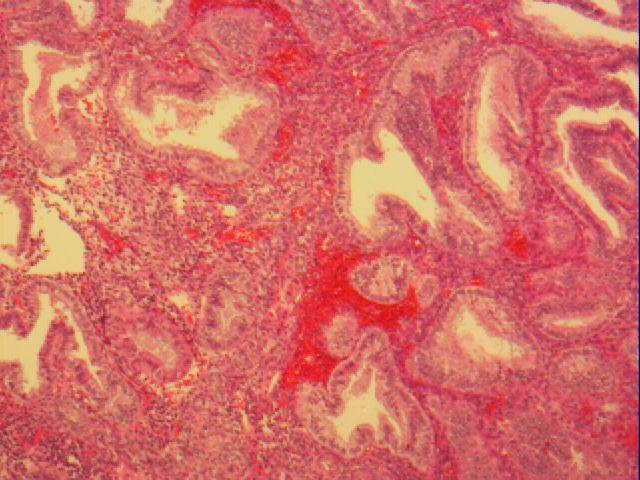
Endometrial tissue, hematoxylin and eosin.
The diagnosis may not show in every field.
Diagnosis: secretory-phase endometrium.